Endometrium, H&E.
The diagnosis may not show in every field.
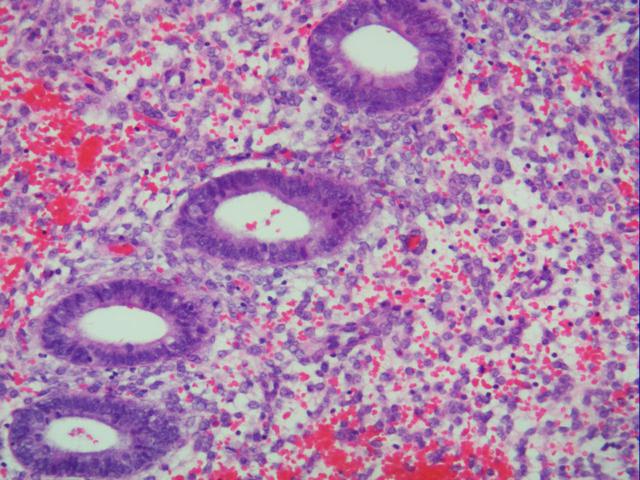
The tissue shows proliferative-phase endometrium.